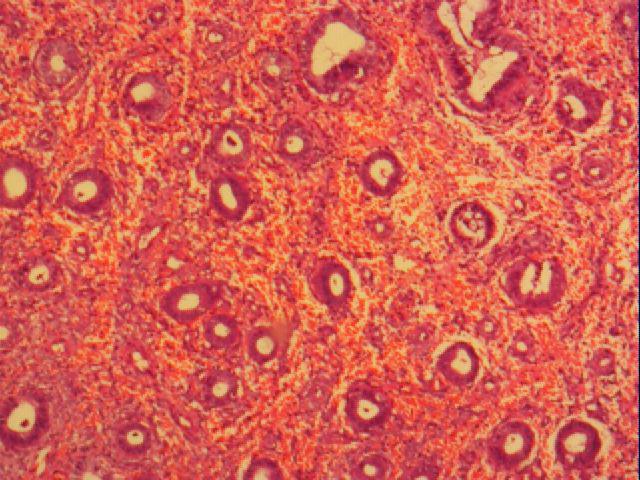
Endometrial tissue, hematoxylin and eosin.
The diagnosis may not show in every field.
Impression: normal endometrium, proliferative (follicular) phase.